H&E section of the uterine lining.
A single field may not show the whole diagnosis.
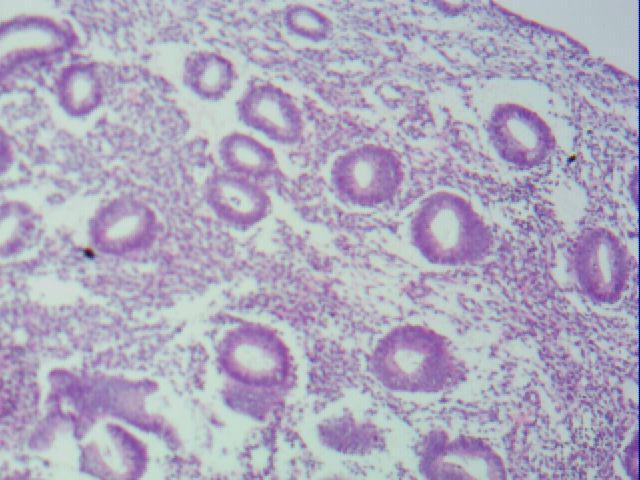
Impression: proliferative-phase endometrium.